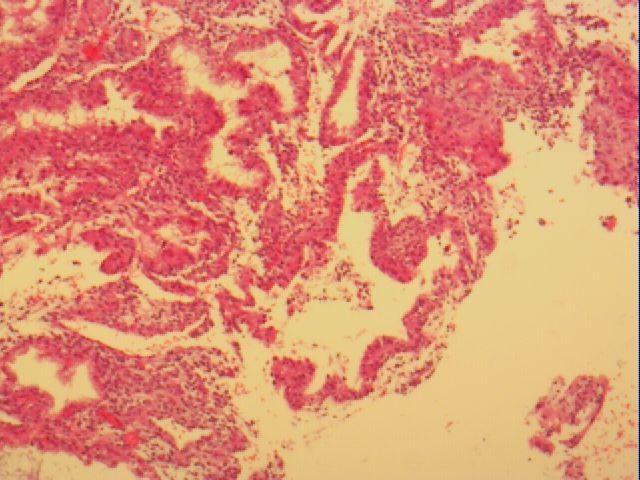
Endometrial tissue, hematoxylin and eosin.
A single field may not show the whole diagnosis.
Appearances are of secretory-phase endometrium.